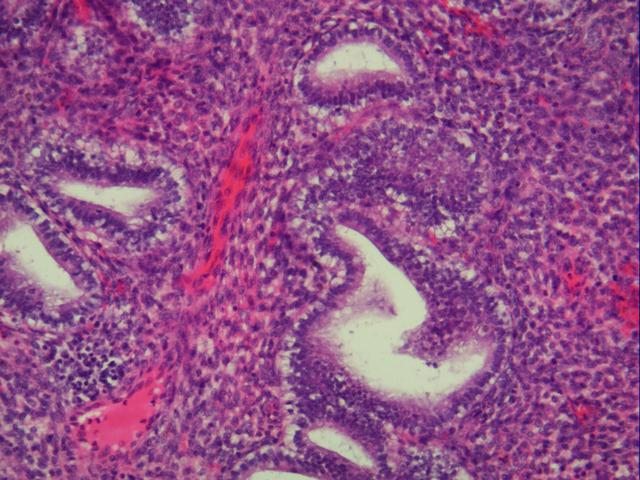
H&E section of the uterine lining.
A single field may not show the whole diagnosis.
Impression: secretory-phase endometrium.